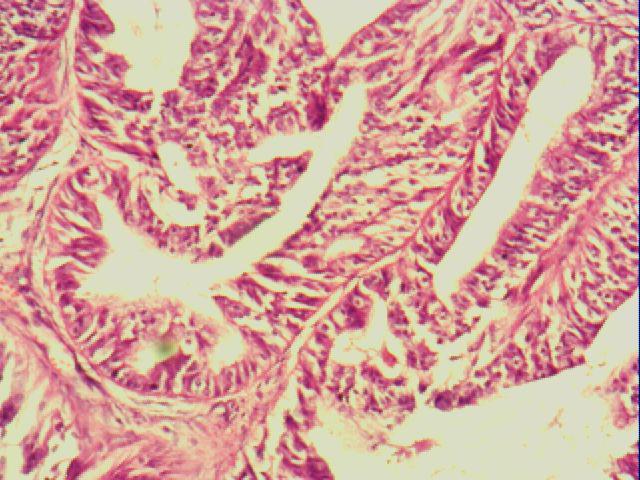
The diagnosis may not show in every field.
Endometrial tissue, hematoxylin and eosin.
Impression: adenocarcinoma of the endometrium.